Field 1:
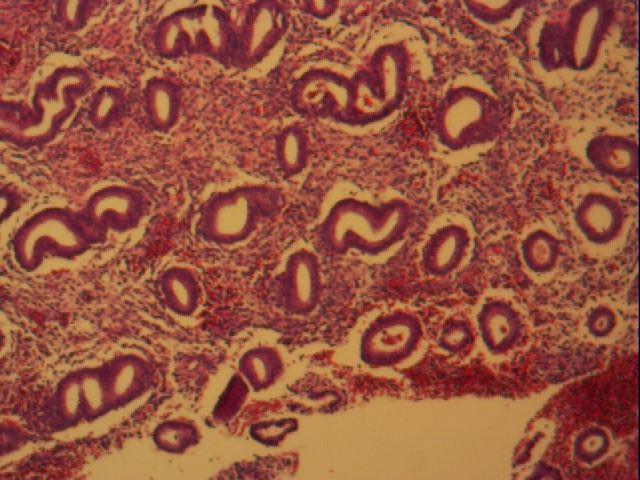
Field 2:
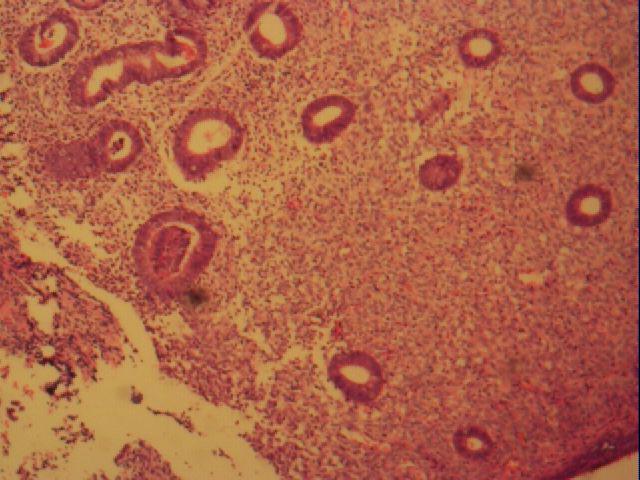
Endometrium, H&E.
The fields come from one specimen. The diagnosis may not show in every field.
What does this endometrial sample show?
Normal proliferative endometrium.